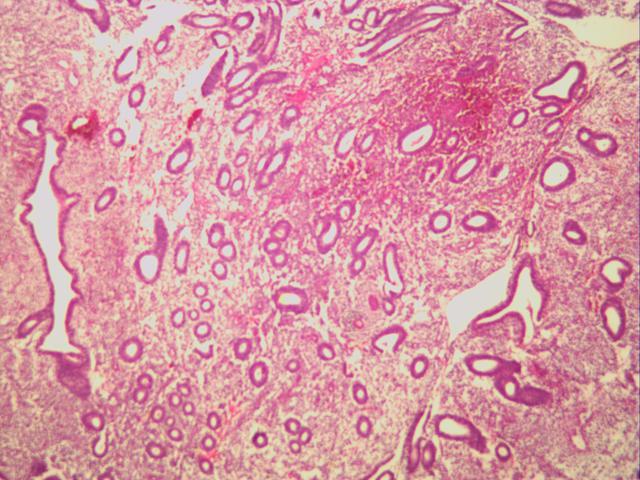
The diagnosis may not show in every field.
Endometrial specimen from hysteroscopy or hysterectomy, H&E.
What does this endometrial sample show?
Normal proliferative endometrium.